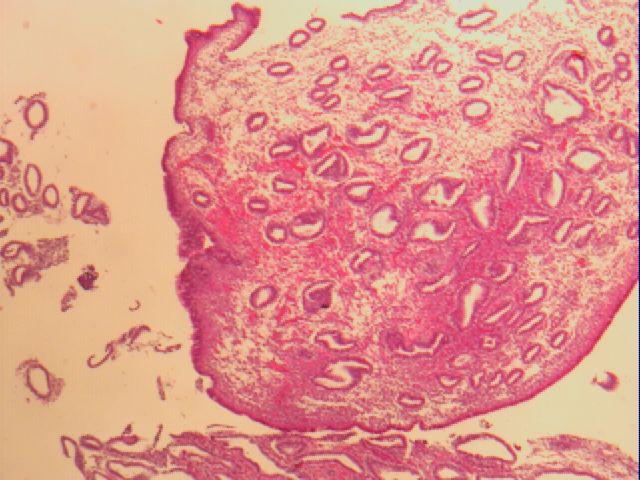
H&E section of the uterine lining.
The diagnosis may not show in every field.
Diagnosis: normal endometrium, secretory (luteal) phase.